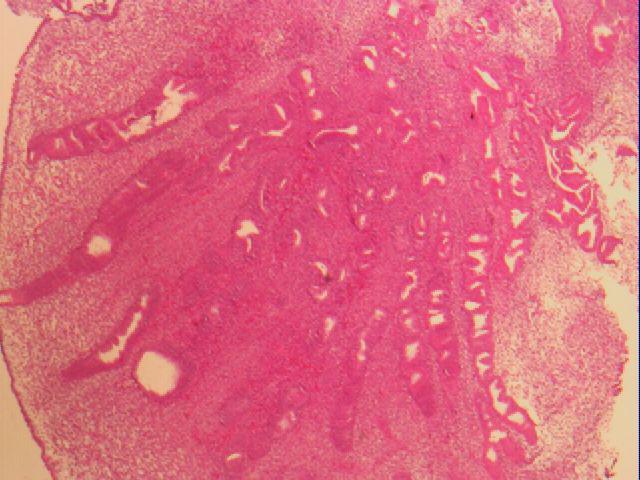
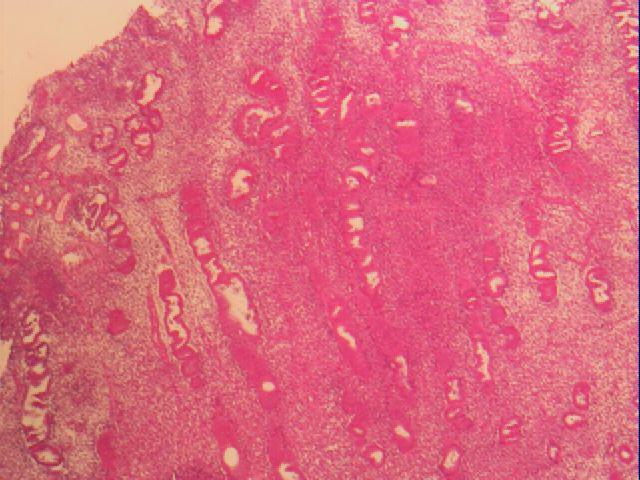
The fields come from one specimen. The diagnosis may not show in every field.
Endometrial specimen from hysteroscopy or hysterectomy, H&E.
Diagnosis: benign endometrial polyp.